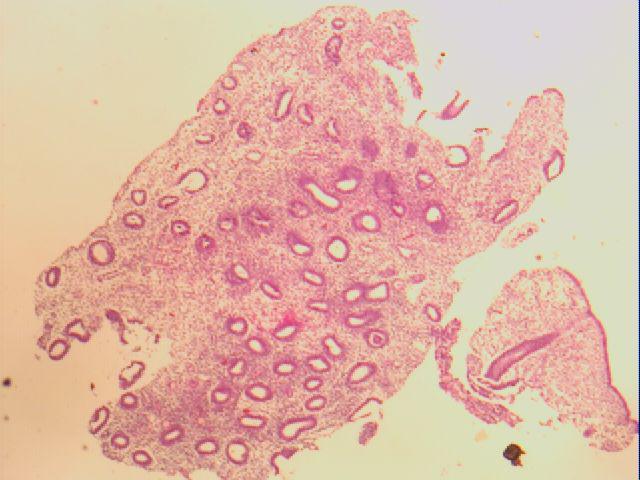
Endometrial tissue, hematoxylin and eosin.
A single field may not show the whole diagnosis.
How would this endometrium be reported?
Endometrial polyp.